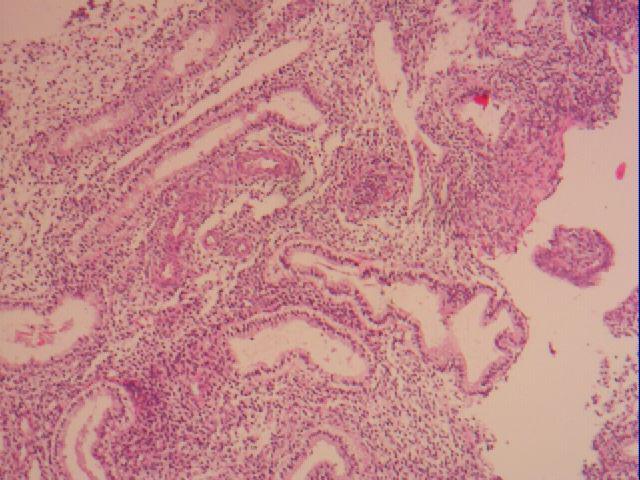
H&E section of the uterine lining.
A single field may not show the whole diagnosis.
Diagnosis: secretory-phase endometrium.